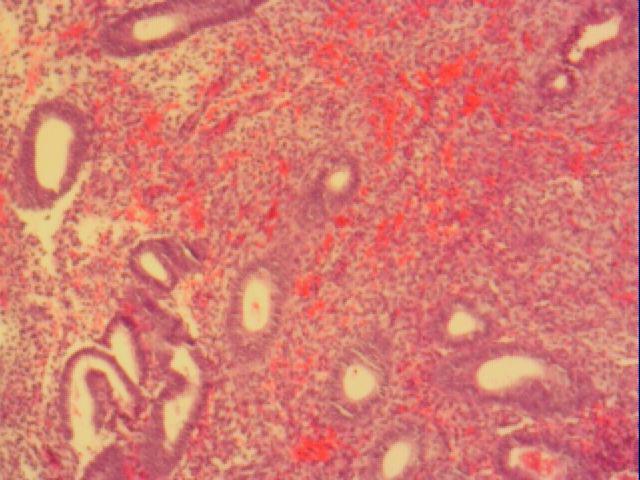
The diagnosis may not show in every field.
Endometrial tissue, hematoxylin and eosin.
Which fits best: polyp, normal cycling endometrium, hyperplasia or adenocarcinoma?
Polyp.